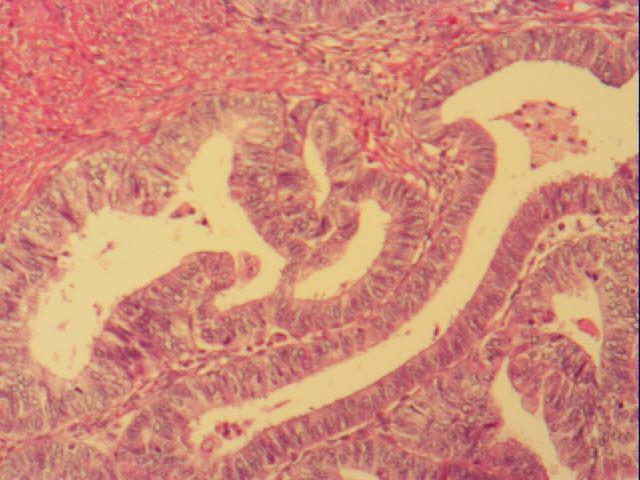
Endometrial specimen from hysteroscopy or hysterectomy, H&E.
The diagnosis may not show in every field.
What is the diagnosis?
Endometrial adenocarcinoma.